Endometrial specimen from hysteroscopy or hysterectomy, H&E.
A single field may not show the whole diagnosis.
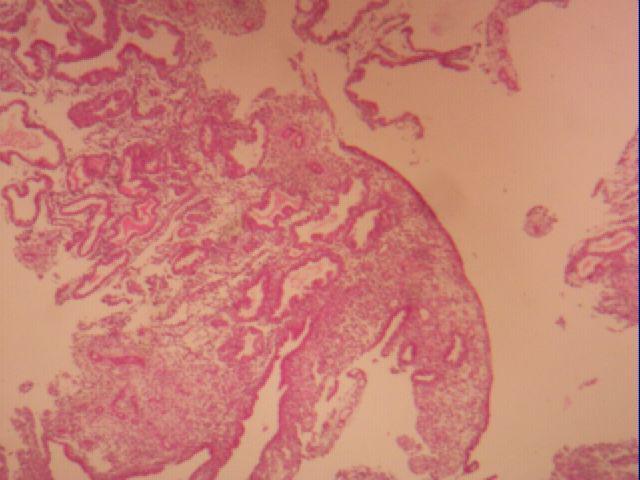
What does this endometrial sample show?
Normal endometrium, secretory (luteal) phase.